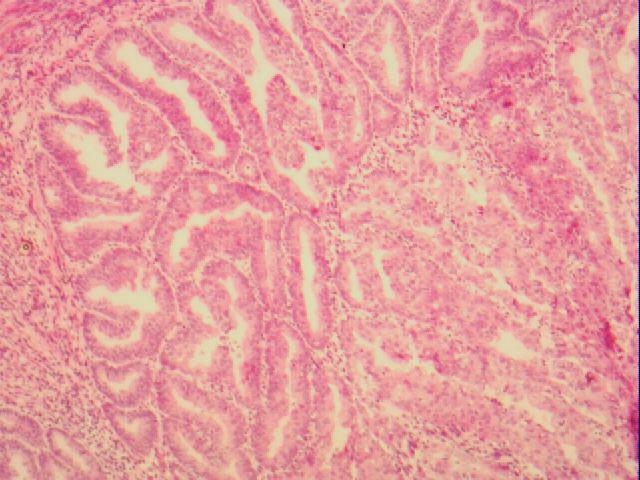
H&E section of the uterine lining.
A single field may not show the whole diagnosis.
Diagnosis: endometrial adenocarcinoma.